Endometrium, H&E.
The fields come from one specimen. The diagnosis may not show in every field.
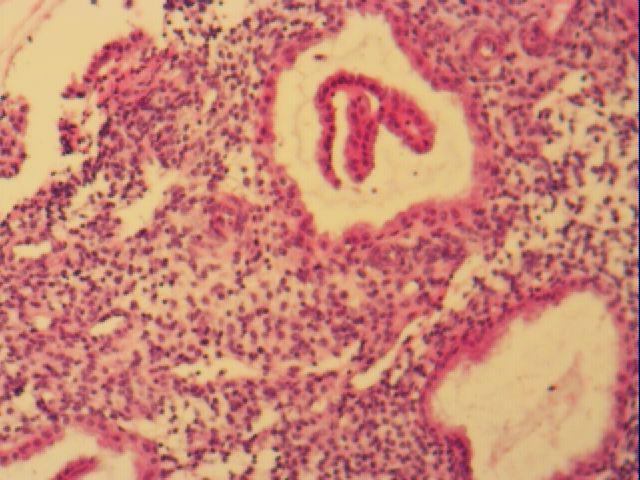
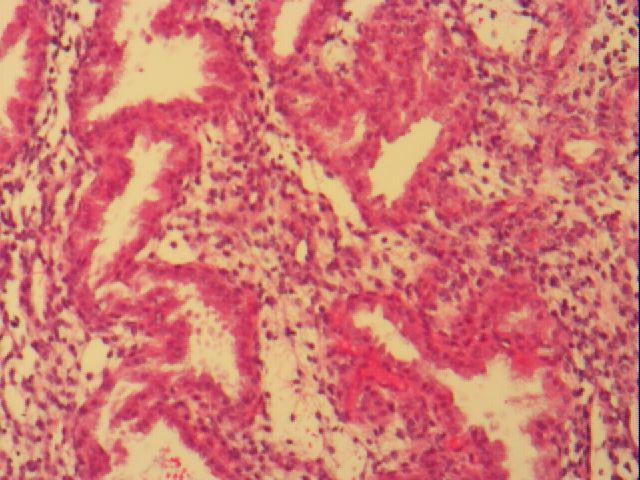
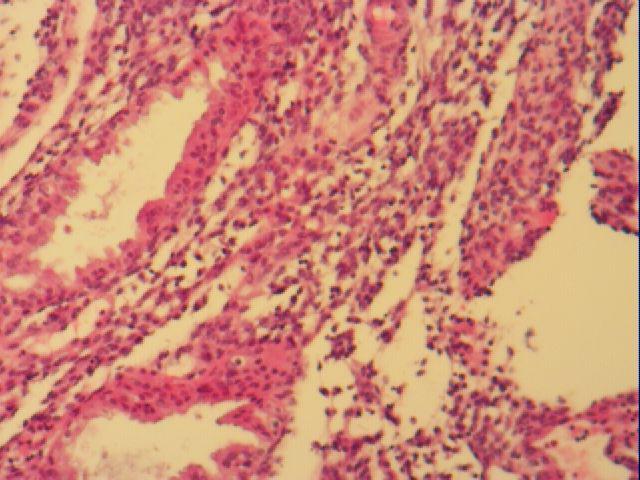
Impression: secretory-phase endometrium.